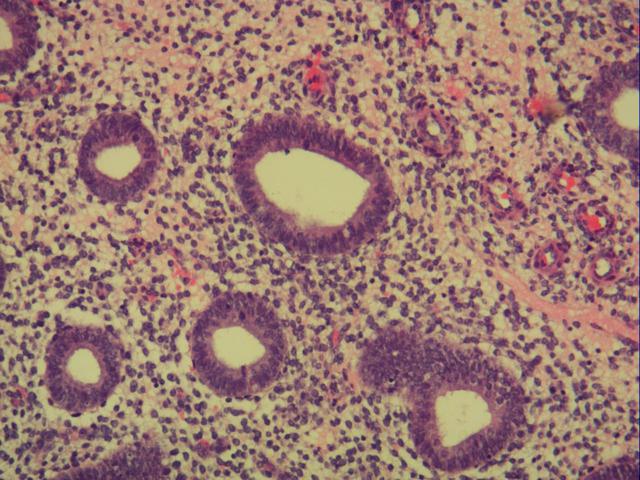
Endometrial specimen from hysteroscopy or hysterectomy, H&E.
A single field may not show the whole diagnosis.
Diagnosis: proliferative-phase endometrium.